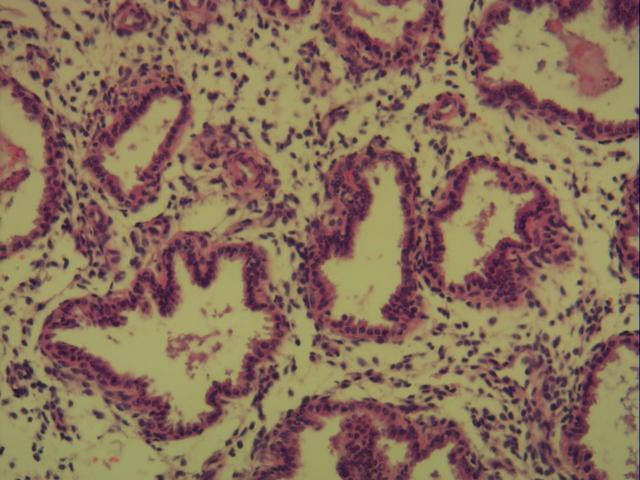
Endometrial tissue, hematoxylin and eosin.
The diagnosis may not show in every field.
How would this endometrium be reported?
Normal endometrium, secretory (luteal) phase.